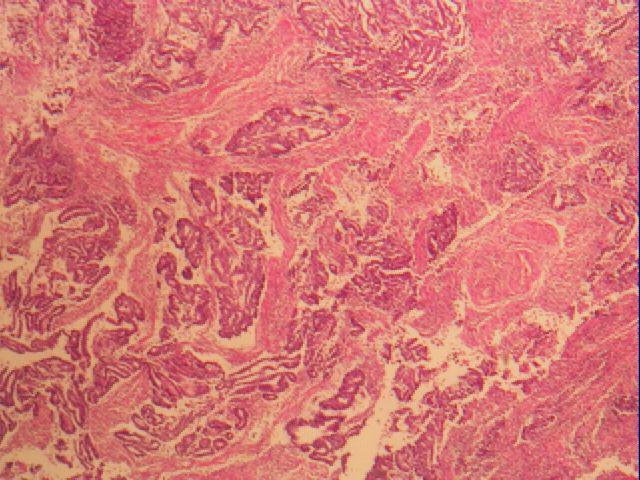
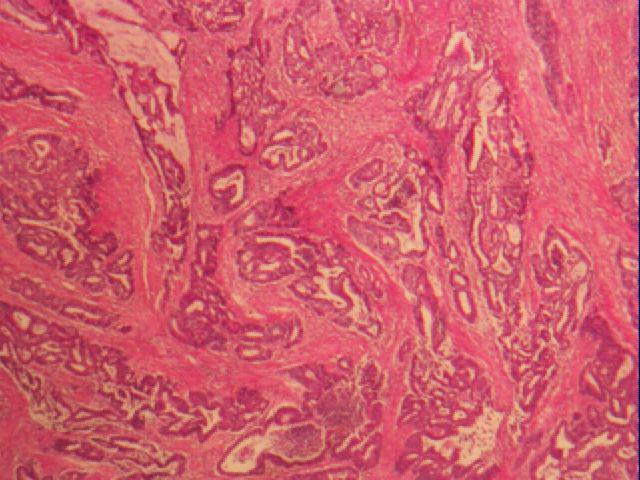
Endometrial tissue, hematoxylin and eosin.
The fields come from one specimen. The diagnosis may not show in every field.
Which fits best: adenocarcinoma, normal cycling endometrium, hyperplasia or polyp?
Adenocarcinoma.